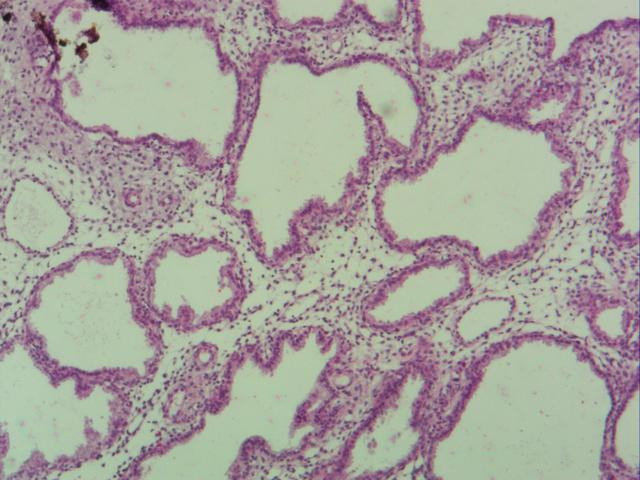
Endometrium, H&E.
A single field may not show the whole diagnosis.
Impression: secretory-phase endometrium.